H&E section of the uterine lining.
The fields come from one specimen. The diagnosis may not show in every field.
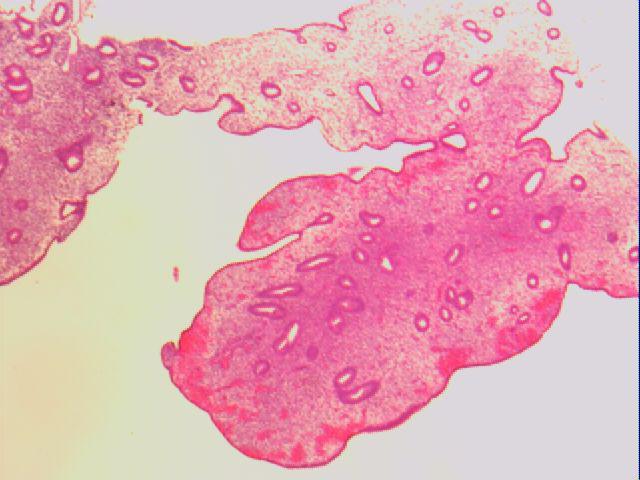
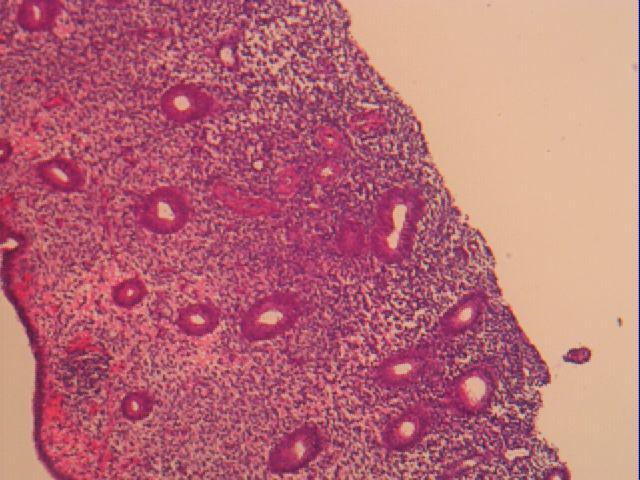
Appearances are of normal endometrium, proliferative (follicular) phase.